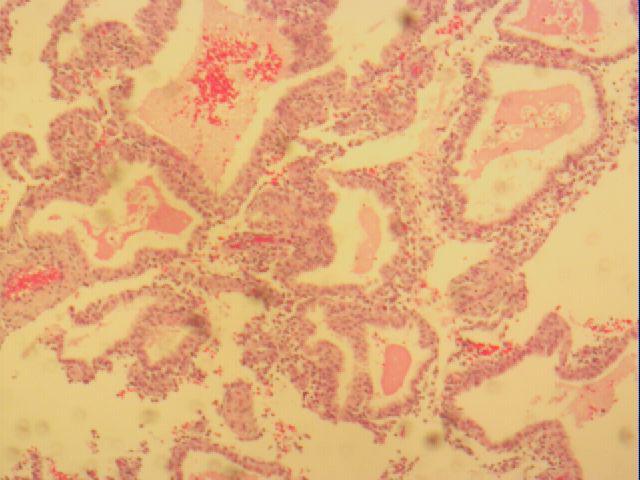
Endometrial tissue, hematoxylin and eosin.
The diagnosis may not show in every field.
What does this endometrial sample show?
Normal endometrium, secretory (luteal) phase.